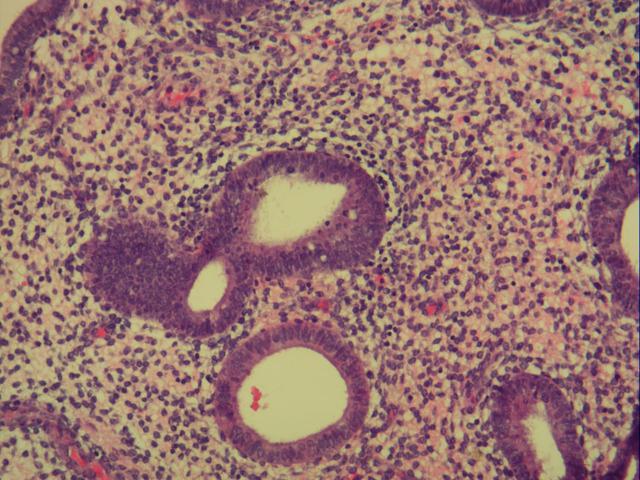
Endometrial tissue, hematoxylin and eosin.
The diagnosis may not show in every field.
Impression: normal endometrium, proliferative (follicular) phase.